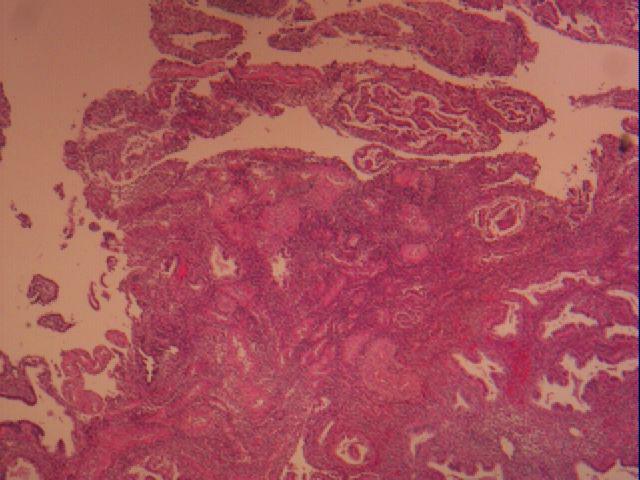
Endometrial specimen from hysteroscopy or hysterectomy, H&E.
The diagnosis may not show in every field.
Impression: normal endometrium, secretory (luteal) phase.